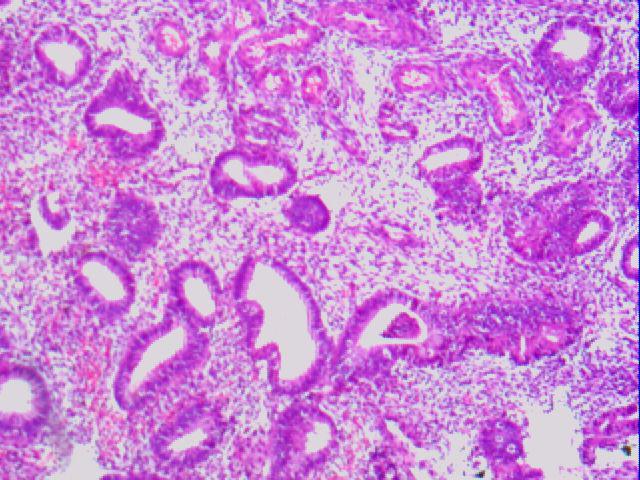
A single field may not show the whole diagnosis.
Endometrial tissue, hematoxylin and eosin.
The tissue shows an endometrial polyp.